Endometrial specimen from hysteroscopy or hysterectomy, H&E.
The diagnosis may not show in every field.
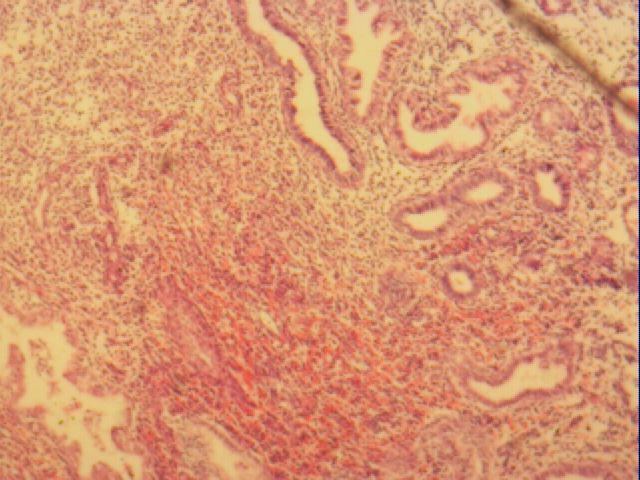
Diagnosis: normal secretory endometrium.